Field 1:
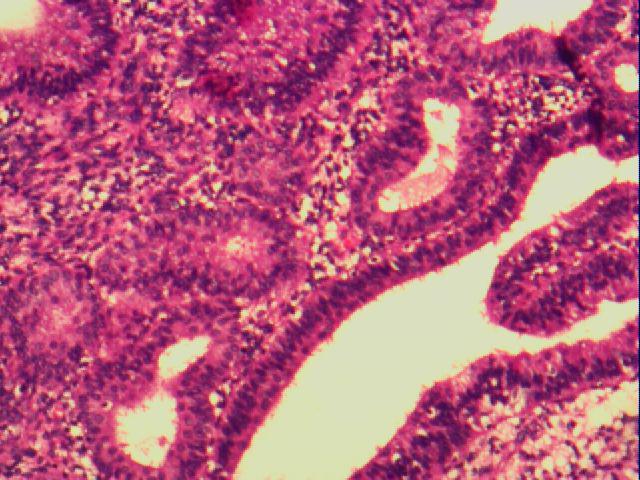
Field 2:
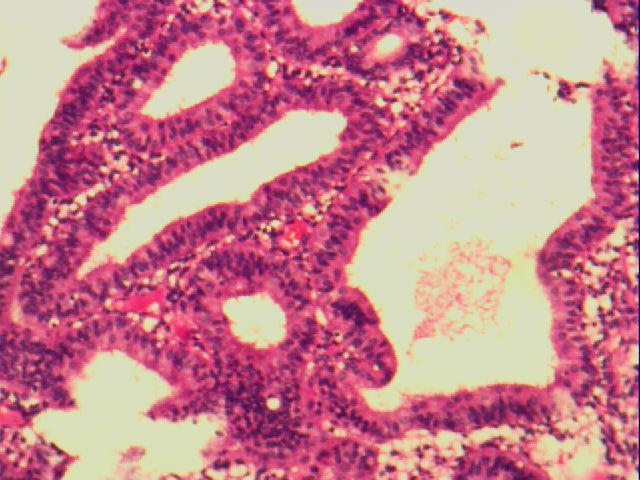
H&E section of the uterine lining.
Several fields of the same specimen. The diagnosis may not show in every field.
Impression: endometrial hyperplasia, complex pattern.